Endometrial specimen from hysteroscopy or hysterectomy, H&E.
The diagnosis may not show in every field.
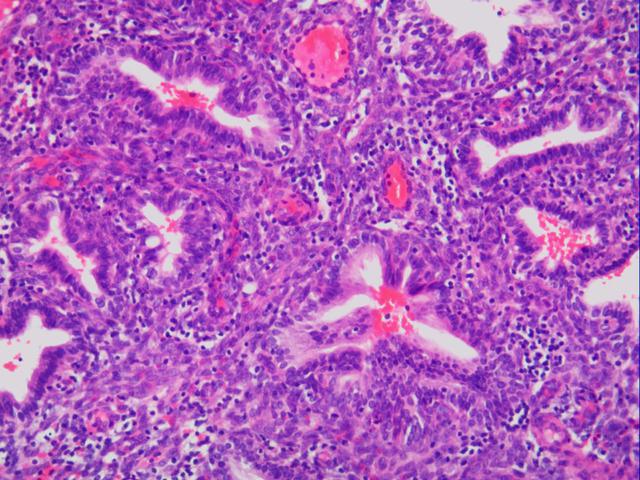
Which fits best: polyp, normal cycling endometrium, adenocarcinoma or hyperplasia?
Polyp.